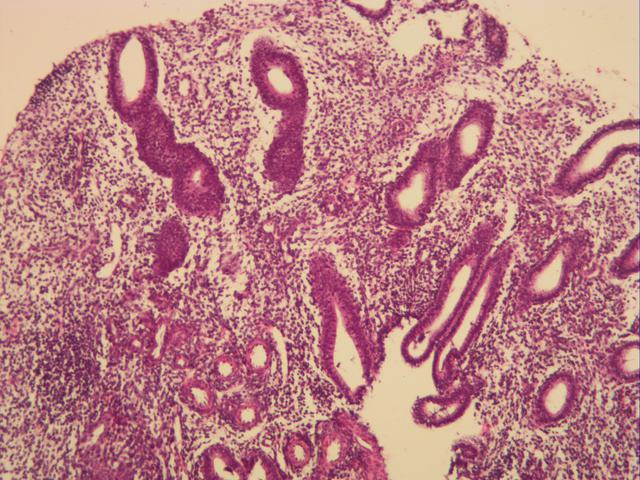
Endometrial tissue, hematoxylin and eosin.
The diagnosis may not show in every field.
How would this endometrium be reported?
Normal endometrium, proliferative (follicular) phase.